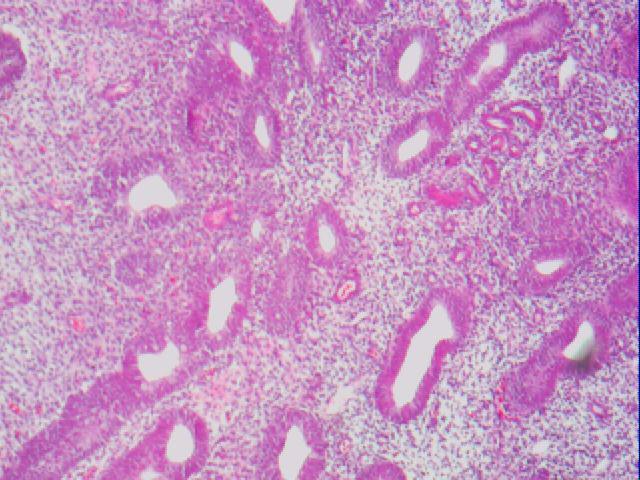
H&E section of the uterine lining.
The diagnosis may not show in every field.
Impression: endometrial polyp.